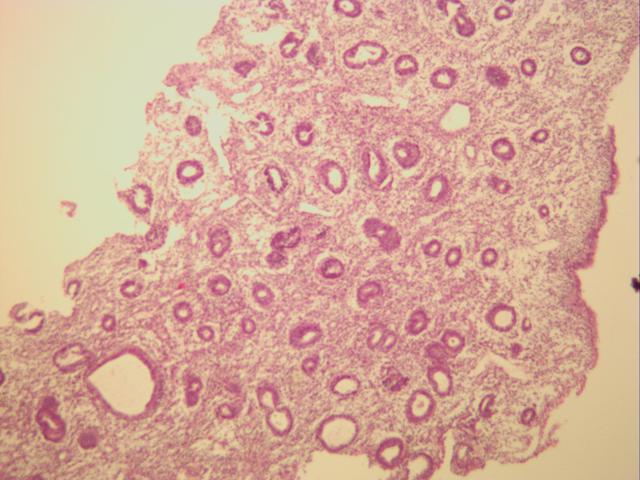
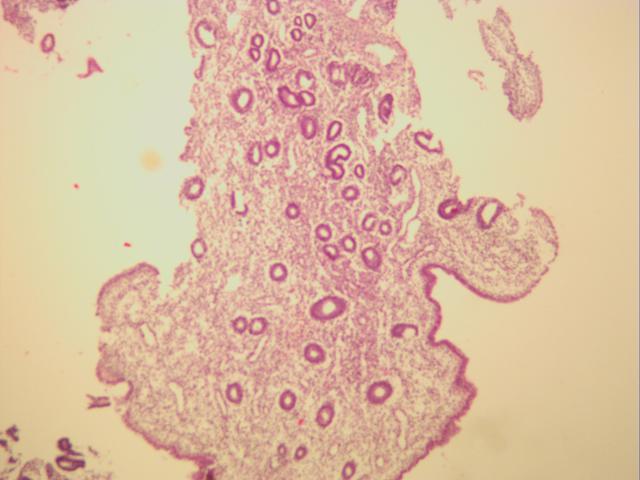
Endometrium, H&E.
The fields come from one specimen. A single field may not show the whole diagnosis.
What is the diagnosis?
Normal proliferative endometrium.